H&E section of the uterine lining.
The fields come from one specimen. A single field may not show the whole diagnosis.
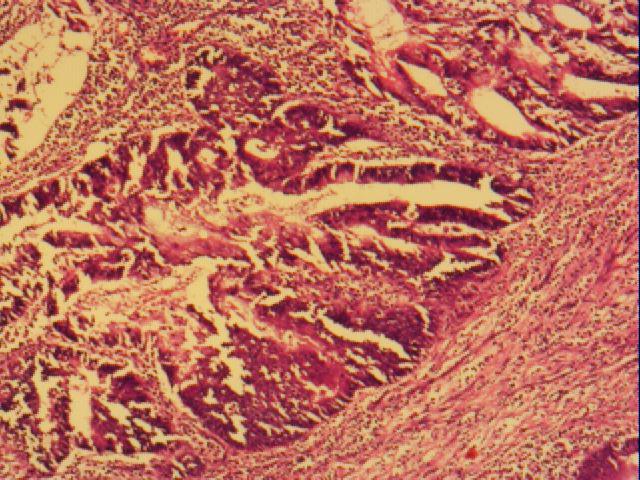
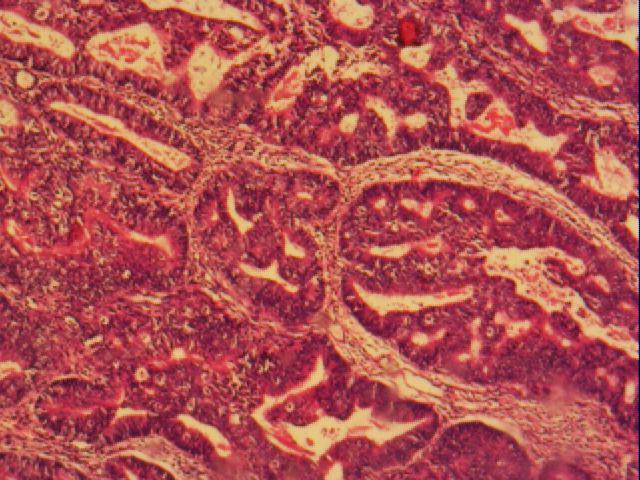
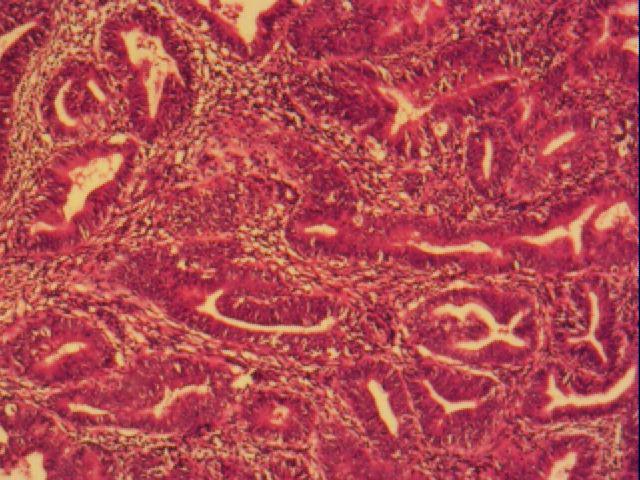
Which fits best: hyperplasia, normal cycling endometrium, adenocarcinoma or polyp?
Adenocarcinoma.